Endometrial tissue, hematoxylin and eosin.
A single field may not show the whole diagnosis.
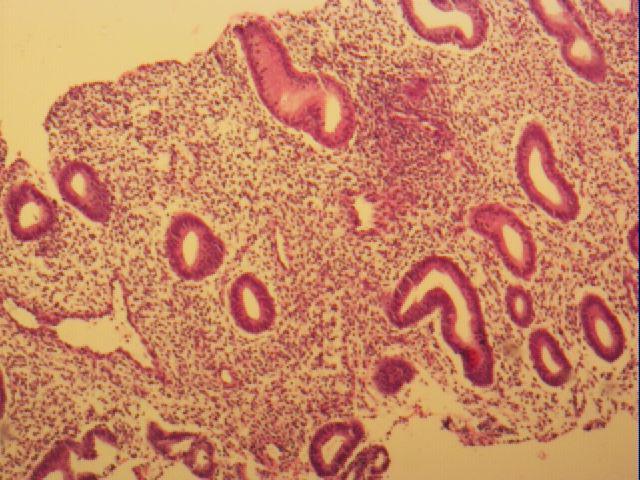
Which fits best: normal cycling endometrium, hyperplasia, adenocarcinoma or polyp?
Normal cycling endometrium.
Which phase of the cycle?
Proliferative.